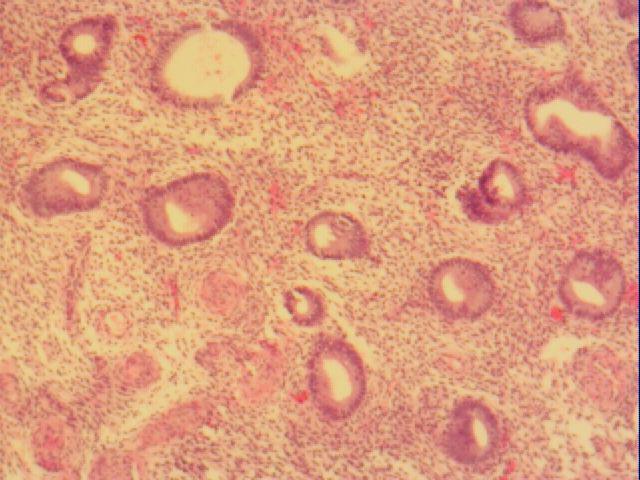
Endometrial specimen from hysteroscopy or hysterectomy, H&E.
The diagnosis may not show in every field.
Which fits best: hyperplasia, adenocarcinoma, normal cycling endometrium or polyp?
Polyp.